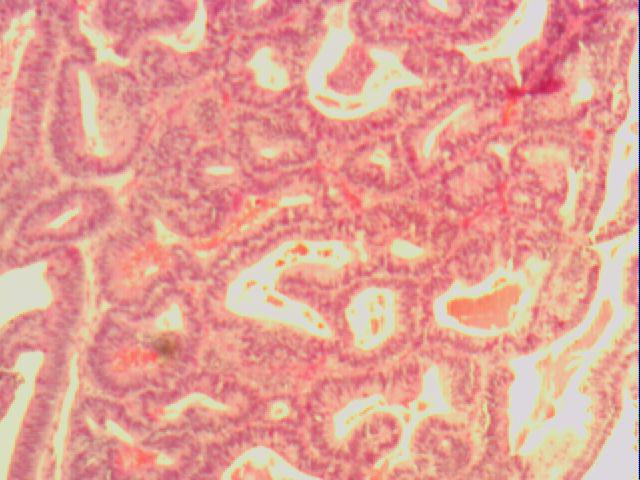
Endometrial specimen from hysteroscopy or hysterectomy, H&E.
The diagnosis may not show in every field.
Diagnosis: complex endometrial hyperplasia.